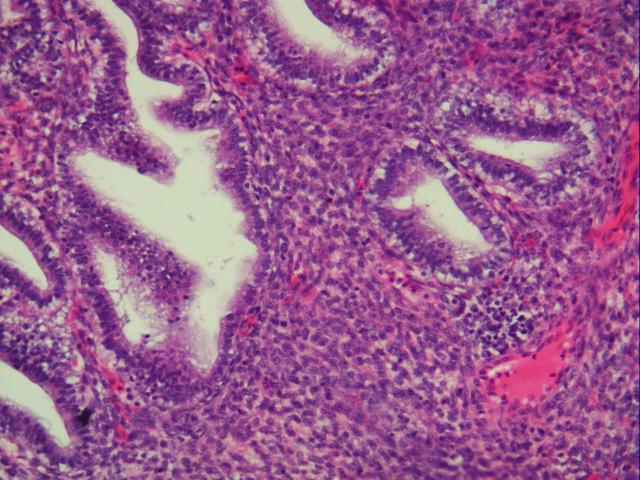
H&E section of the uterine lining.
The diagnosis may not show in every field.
Appearances are of normal secretory endometrium.